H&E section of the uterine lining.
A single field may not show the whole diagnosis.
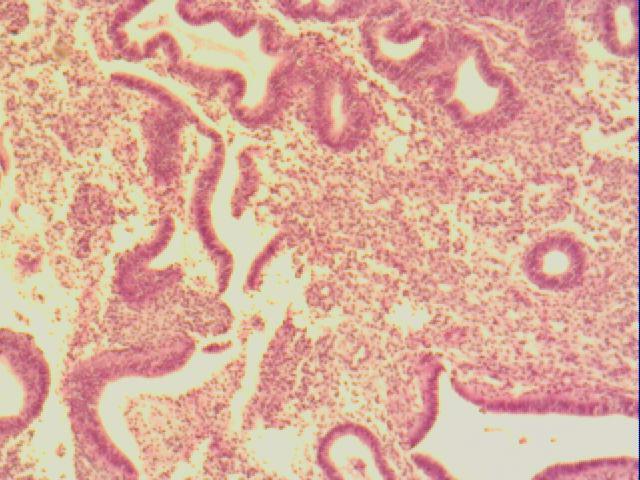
The tissue shows normal endometrium, proliferative (follicular) phase.